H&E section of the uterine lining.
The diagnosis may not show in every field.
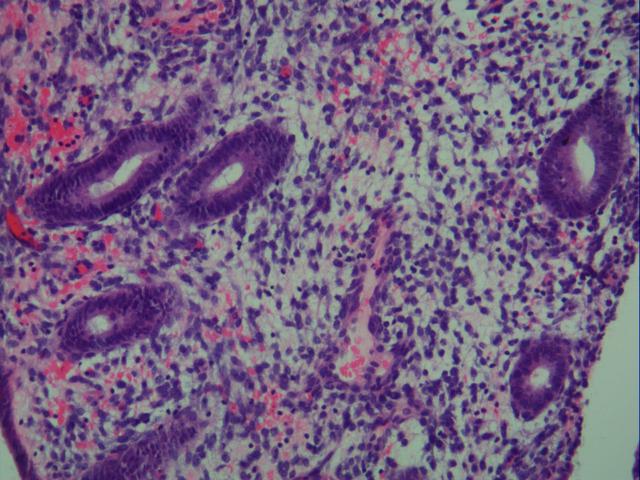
Impression: normal proliferative endometrium.